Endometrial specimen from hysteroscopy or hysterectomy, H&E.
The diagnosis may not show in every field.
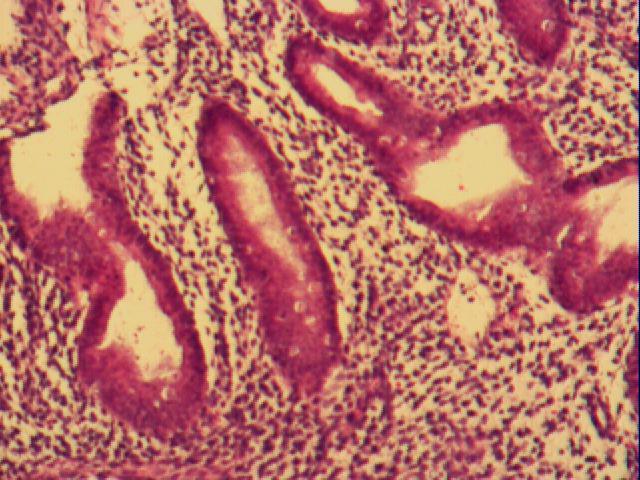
Diagnosis: endometrial hyperplasia, complex pattern.